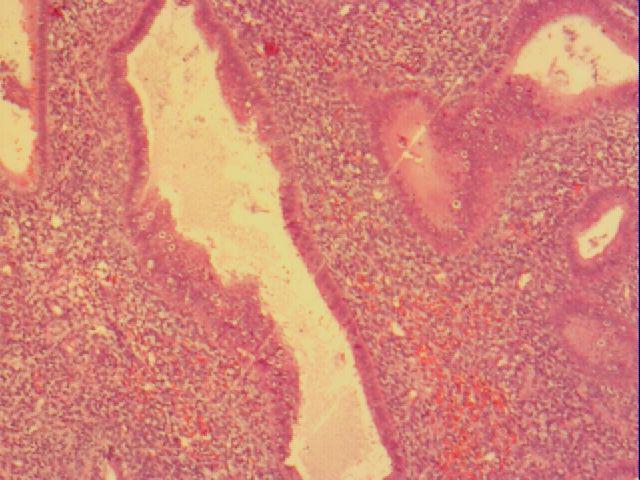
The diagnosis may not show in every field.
Endometrium, H&E.
Appearances are of a benign endometrial polyp.